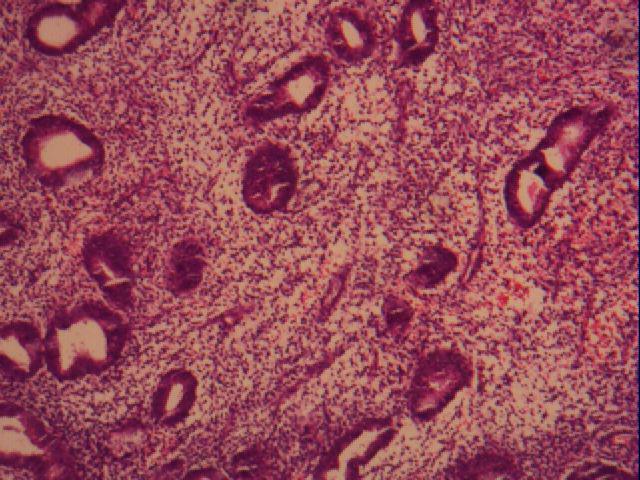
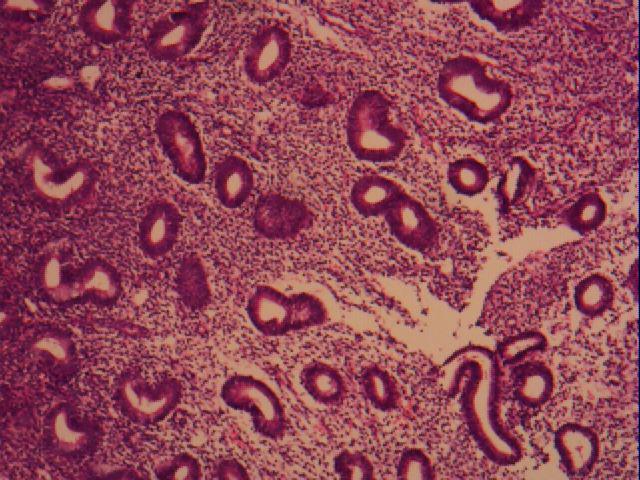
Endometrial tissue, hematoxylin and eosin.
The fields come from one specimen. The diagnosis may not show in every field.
Diagnosis: normal endometrium, proliferative (follicular) phase.